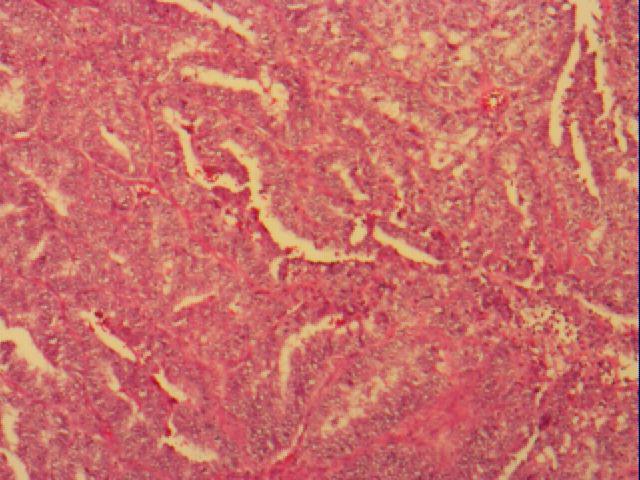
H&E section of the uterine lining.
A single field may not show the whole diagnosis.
Impression: adenocarcinoma of the endometrium.